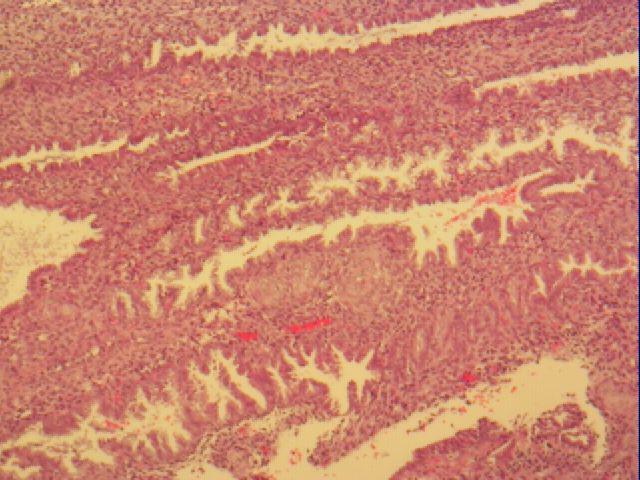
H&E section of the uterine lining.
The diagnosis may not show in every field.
Appearances are of normal secretory endometrium.